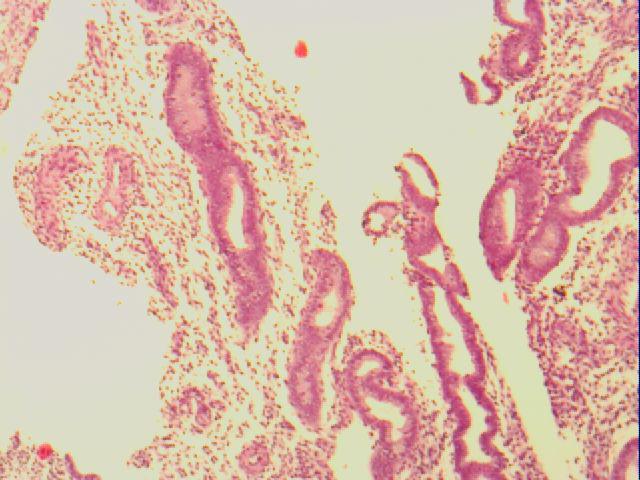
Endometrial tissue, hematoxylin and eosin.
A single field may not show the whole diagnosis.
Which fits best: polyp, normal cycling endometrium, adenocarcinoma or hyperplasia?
Polyp.